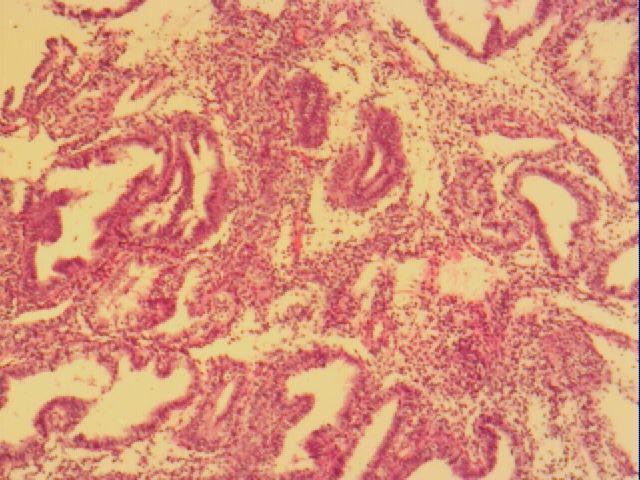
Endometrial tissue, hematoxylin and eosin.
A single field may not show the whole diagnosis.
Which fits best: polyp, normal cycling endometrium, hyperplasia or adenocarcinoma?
Normal cycling endometrium.
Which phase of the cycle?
Secretory.